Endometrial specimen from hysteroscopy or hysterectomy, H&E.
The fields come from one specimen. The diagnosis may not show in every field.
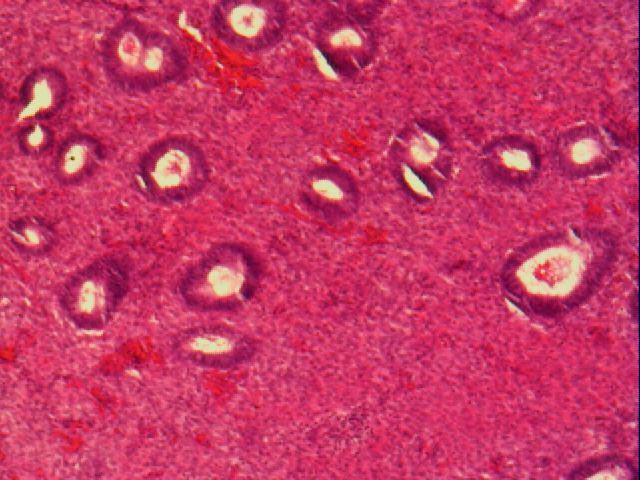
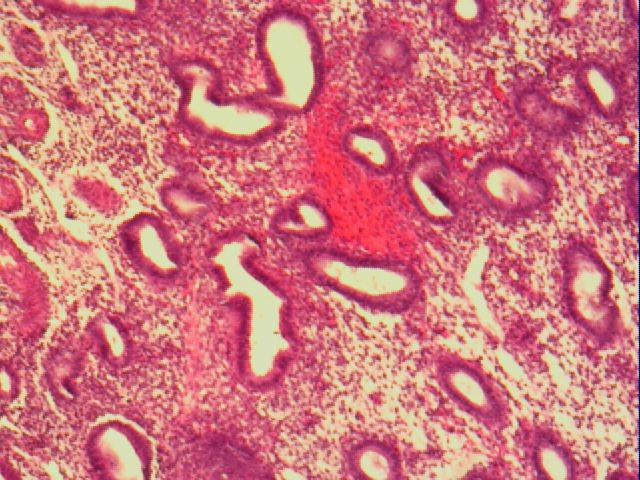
The findings are those of an endometrial polyp.